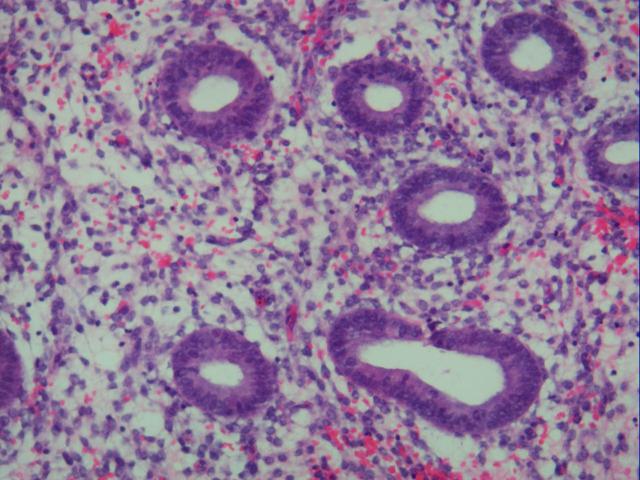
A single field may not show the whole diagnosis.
Endometrium, H&E.
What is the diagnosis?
Proliferative-phase endometrium.